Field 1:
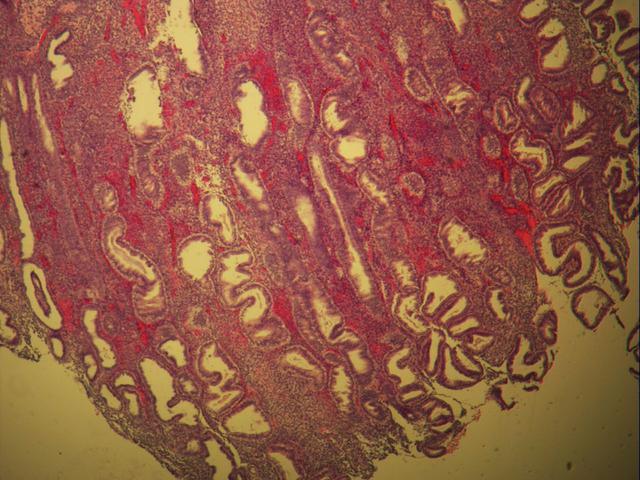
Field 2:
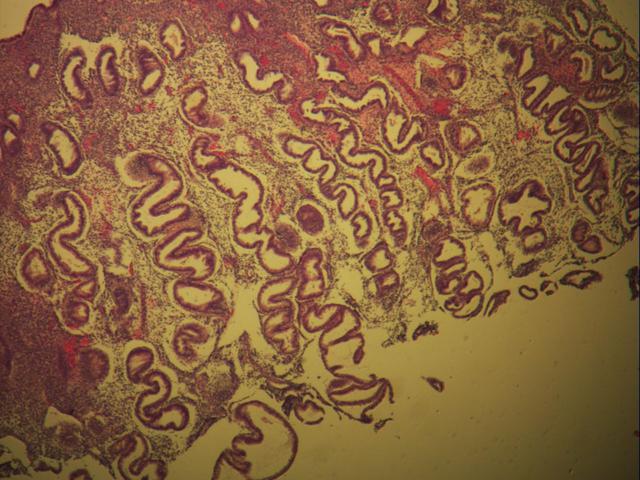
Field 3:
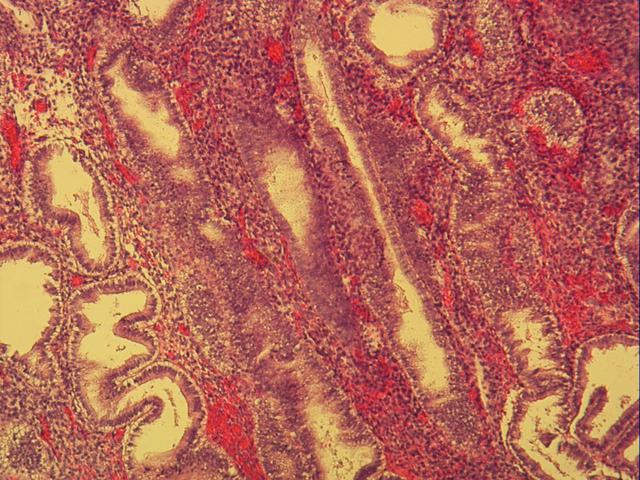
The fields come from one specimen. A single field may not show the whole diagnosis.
Endometrium, H&E.
Diagnosis: normal endometrium, secretory (luteal) phase.